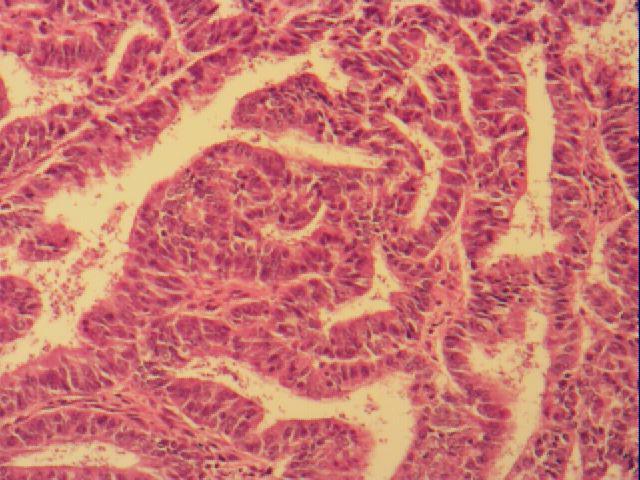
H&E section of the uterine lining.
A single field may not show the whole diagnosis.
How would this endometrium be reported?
Endometrial adenocarcinoma.